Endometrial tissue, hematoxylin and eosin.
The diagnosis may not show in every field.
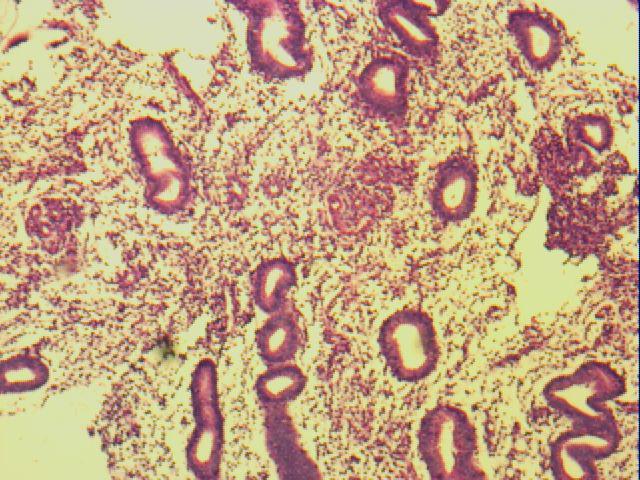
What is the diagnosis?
Benign endometrial polyp.